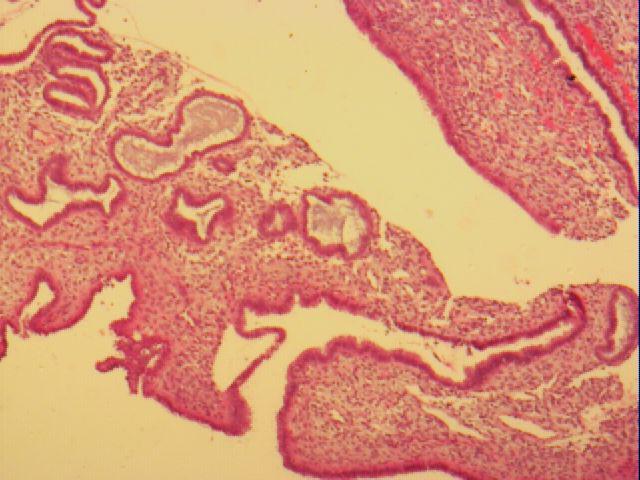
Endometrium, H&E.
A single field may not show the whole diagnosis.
Diagnosis: secretory-phase endometrium.